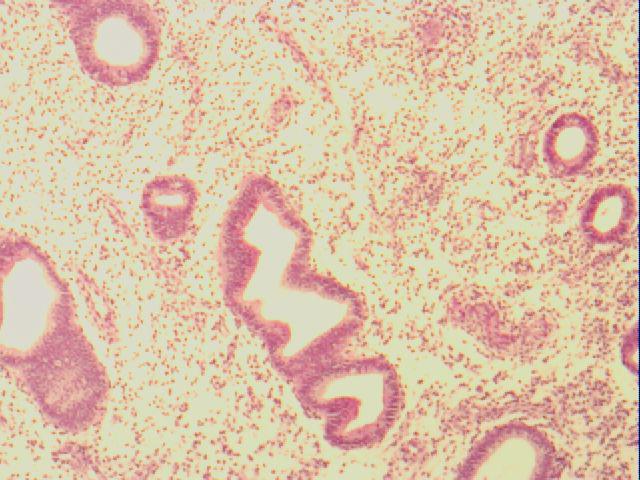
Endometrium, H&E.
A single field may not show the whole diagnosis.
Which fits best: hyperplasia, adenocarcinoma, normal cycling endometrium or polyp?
Normal cycling endometrium.
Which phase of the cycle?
Proliferative.